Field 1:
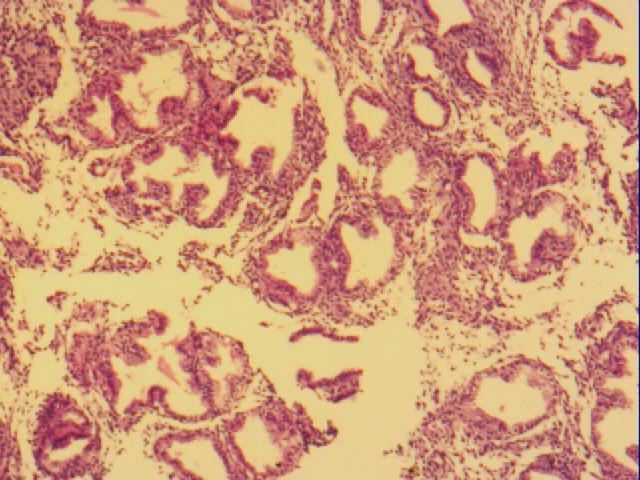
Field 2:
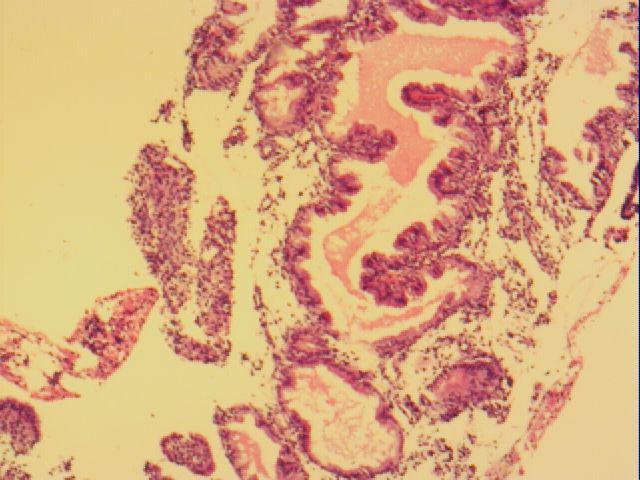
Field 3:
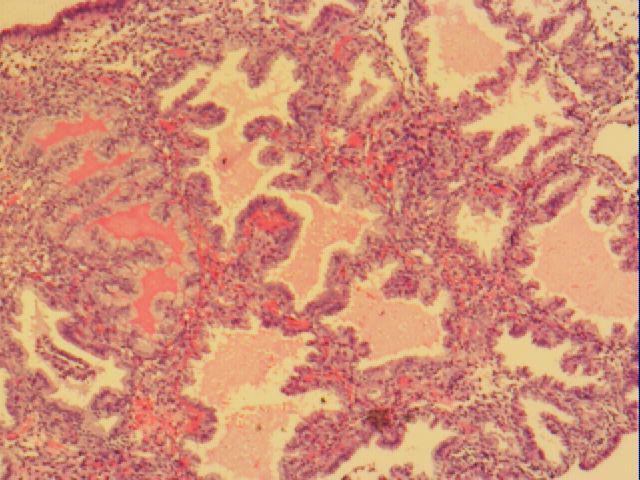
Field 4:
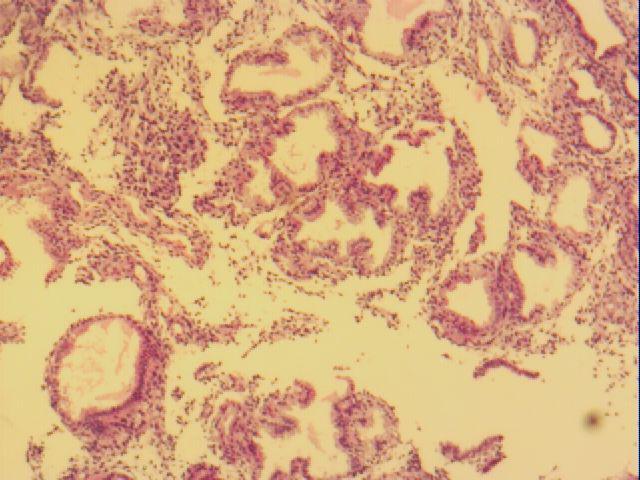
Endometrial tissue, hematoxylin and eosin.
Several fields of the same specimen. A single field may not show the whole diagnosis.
Diagnosis: secretory-phase endometrium.